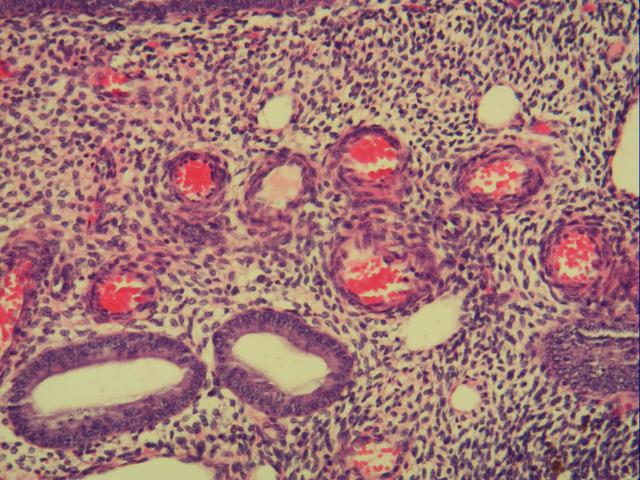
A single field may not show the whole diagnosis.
Endometrial specimen from hysteroscopy or hysterectomy, H&E.
Diagnosis: endometrial polyp.